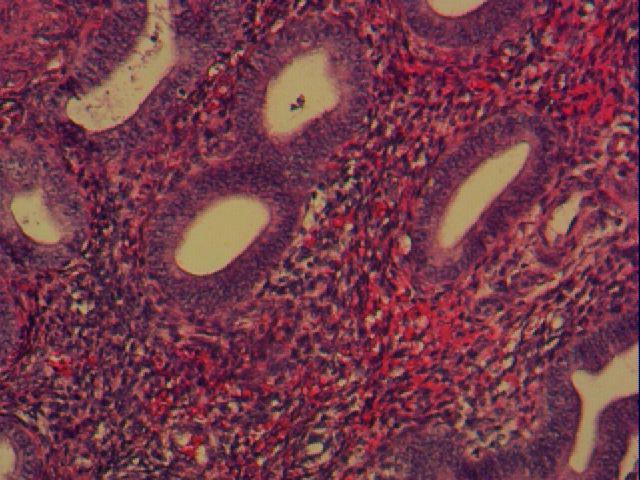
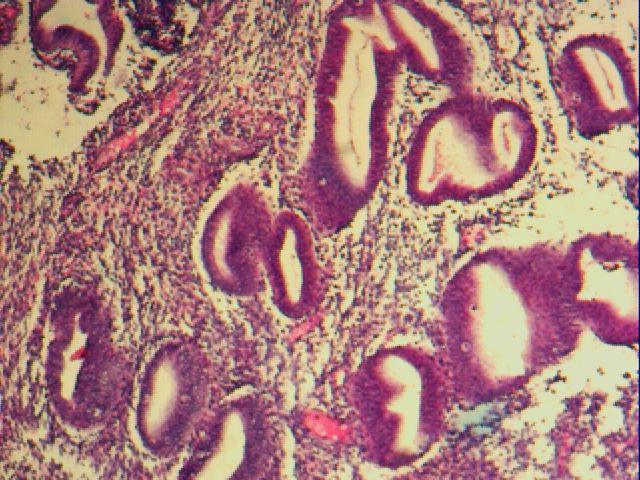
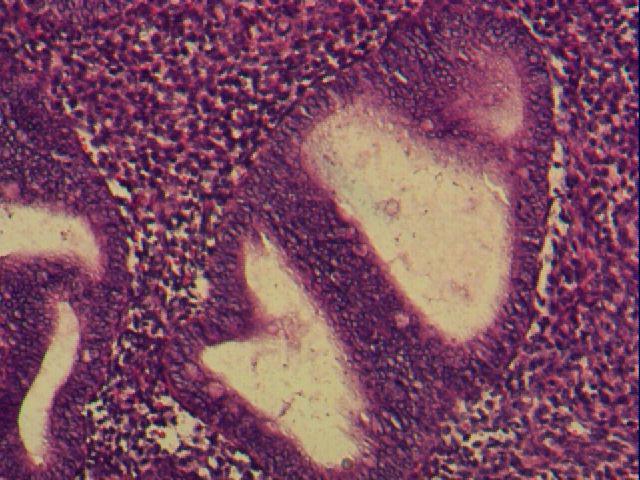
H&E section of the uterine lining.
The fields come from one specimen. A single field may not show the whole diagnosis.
The findings are those of normal endometrium, proliferative (follicular) phase.